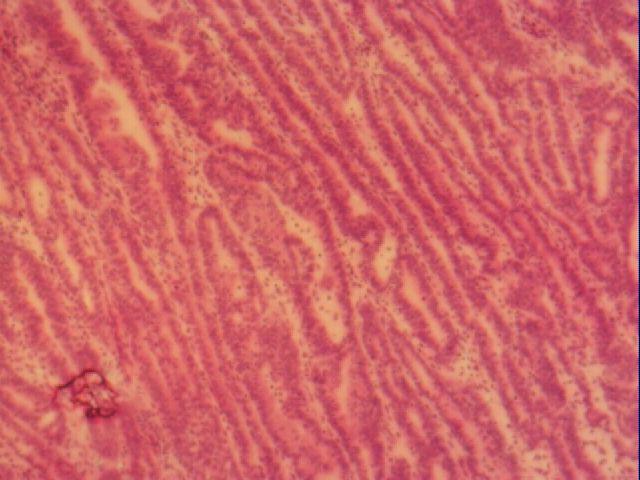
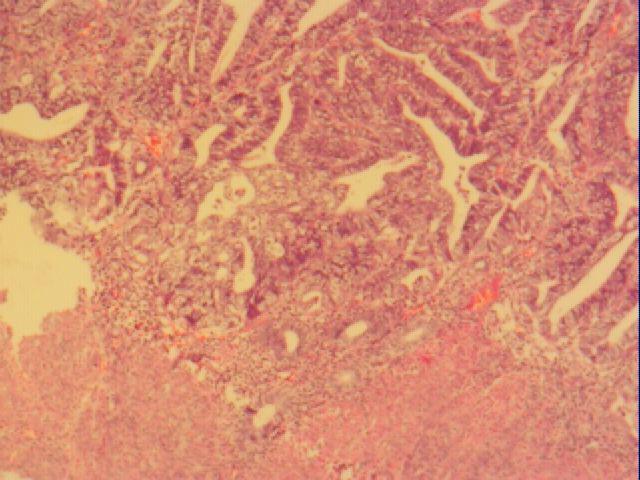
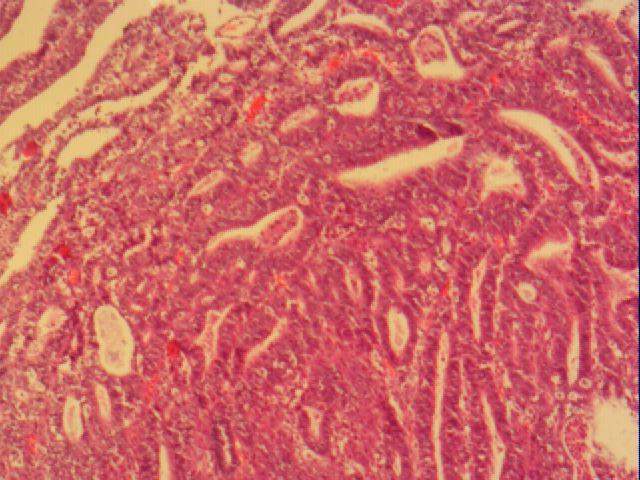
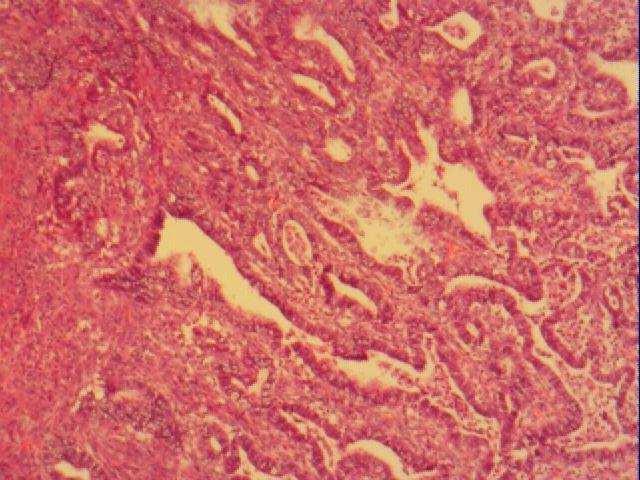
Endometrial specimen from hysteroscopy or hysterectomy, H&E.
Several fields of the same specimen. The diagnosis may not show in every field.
Impression: endometrial adenocarcinoma.